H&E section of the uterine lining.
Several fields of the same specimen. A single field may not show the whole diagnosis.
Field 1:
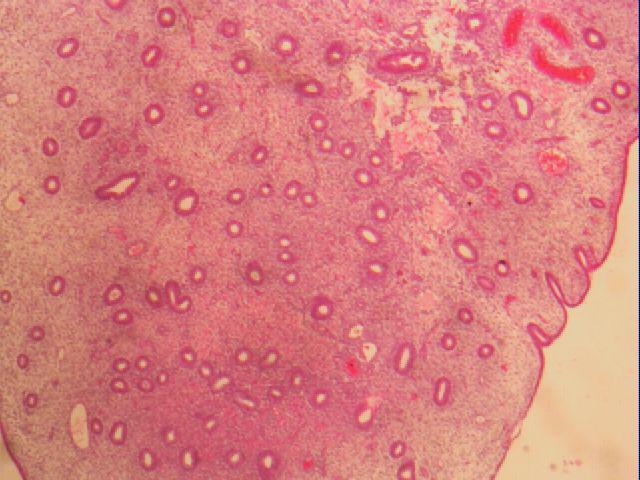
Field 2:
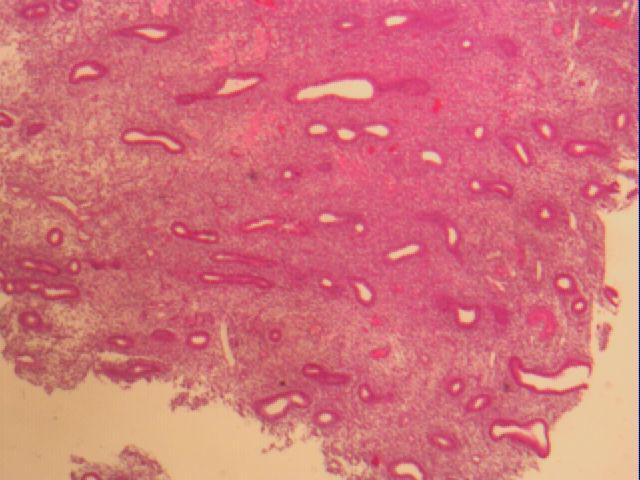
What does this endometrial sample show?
Benign endometrial polyp.